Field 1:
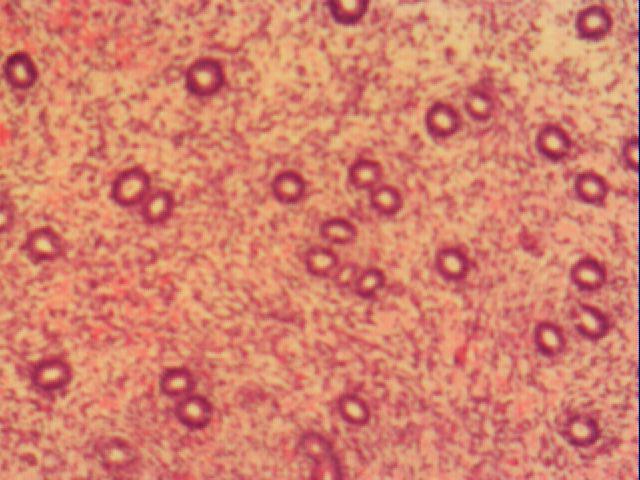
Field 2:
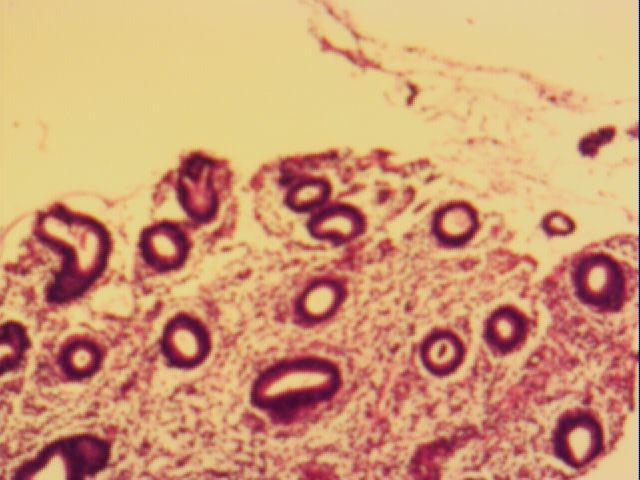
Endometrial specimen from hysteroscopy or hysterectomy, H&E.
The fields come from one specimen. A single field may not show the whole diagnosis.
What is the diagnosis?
Normal proliferative endometrium.